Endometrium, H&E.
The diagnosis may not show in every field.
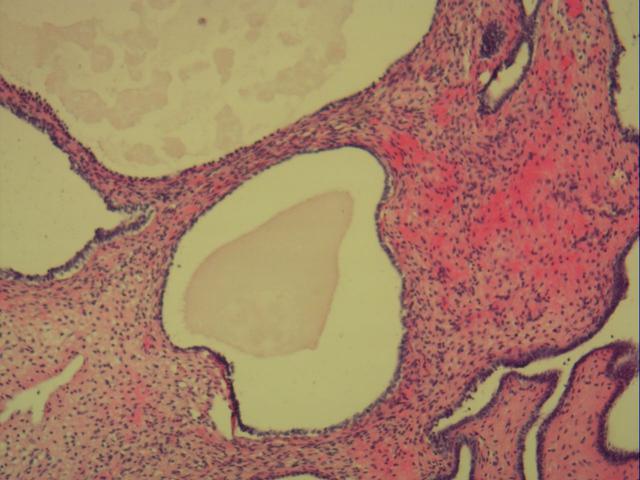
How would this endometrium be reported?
Benign endometrial polyp.